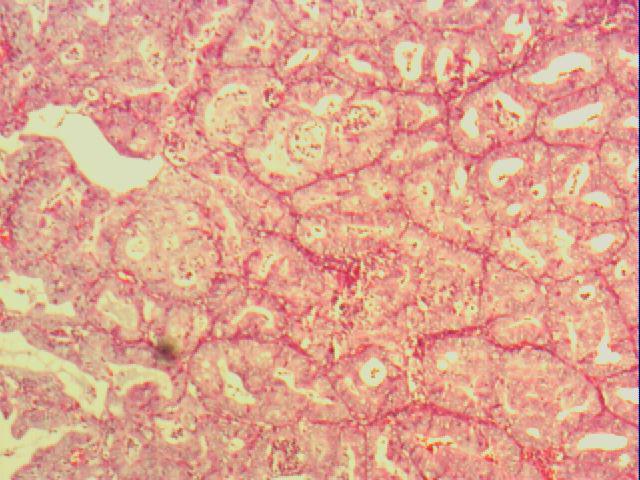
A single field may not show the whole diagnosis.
Endometrial specimen from hysteroscopy or hysterectomy, H&E.
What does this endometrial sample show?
Endometrial adenocarcinoma.